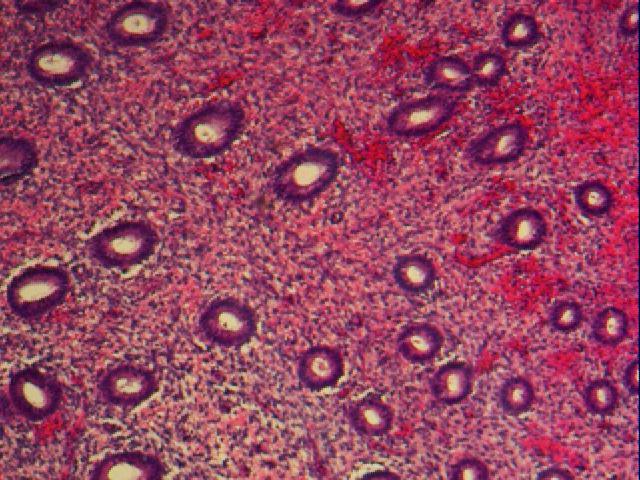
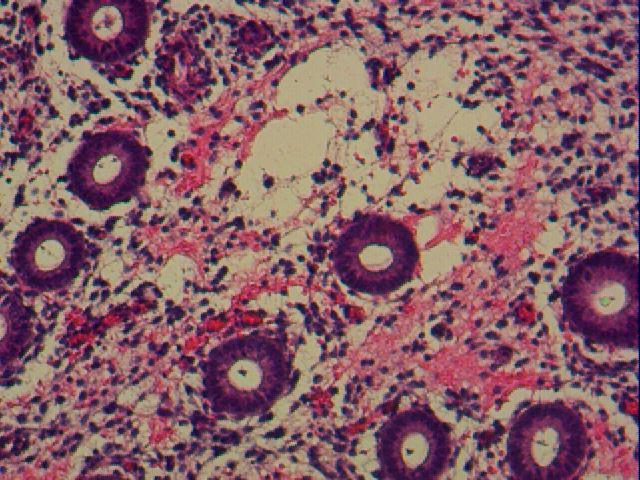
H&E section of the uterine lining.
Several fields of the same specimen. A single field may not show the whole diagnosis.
Appearances are of proliferative-phase endometrium.